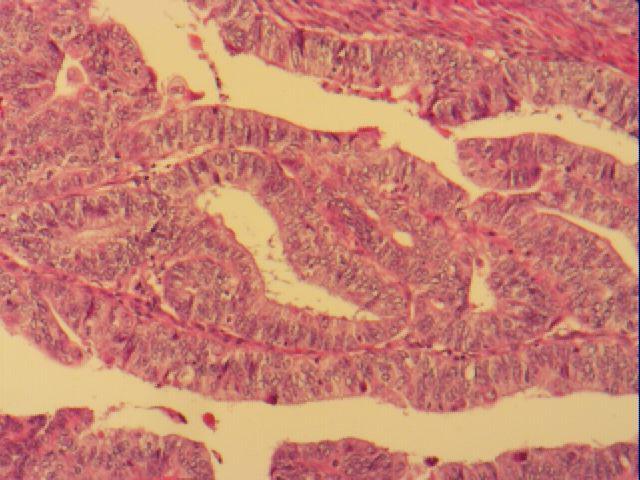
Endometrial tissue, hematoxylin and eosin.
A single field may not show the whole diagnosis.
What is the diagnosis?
Adenocarcinoma of the endometrium.